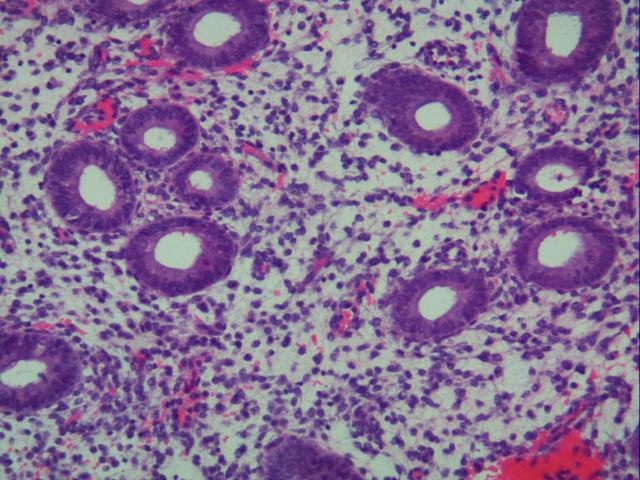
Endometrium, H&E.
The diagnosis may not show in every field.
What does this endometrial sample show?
Proliferative-phase endometrium.